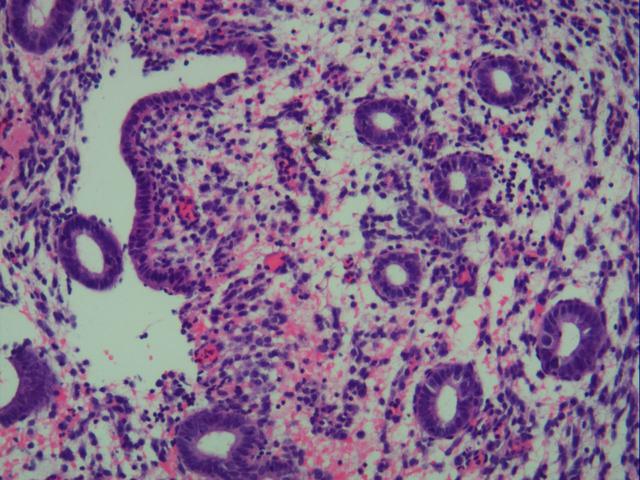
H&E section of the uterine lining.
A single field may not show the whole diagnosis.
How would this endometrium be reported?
Proliferative-phase endometrium.